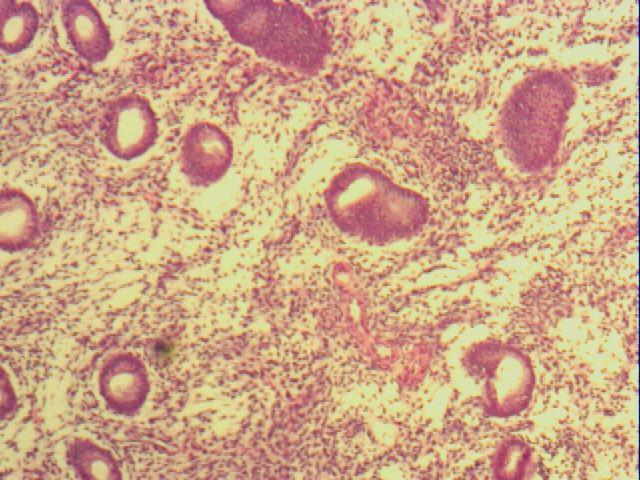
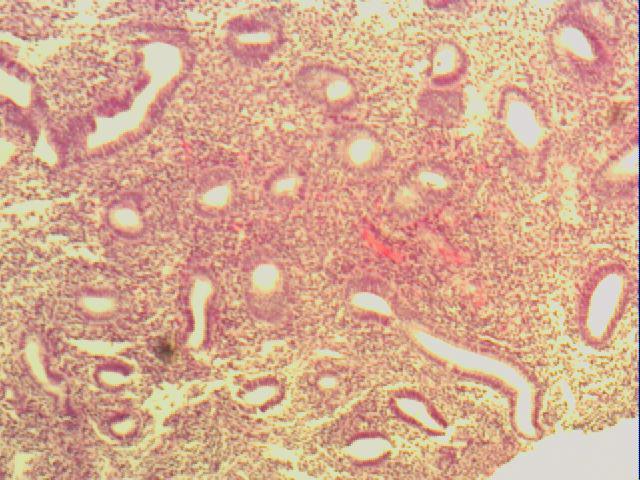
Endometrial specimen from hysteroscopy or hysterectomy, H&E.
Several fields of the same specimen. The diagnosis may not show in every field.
Impression: normal endometrium, proliferative (follicular) phase.